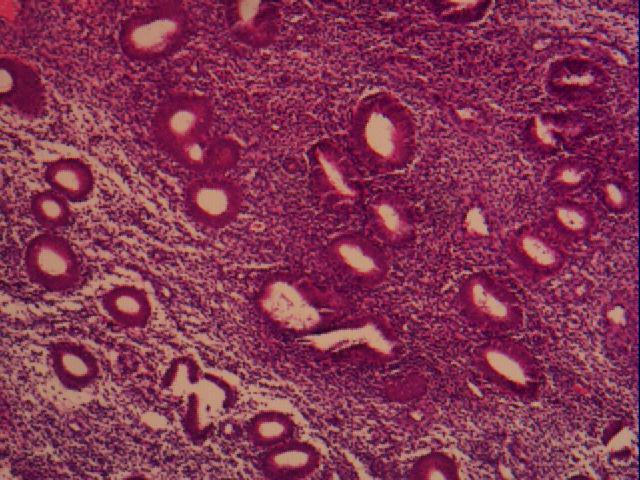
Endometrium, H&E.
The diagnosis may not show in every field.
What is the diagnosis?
Proliferative-phase endometrium.